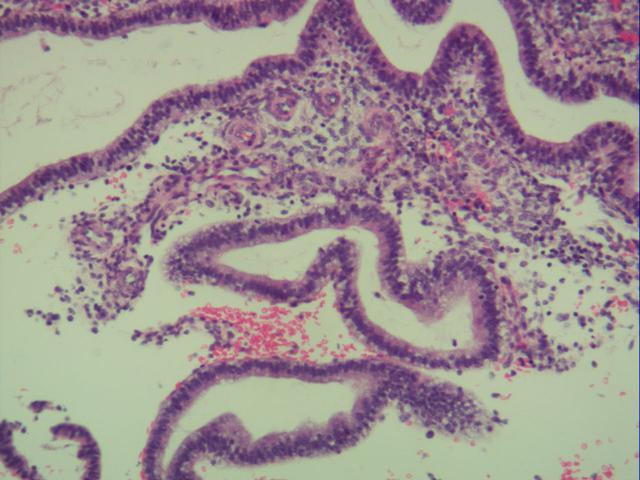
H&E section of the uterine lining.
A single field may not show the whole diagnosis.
The findings are those of normal secretory endometrium.